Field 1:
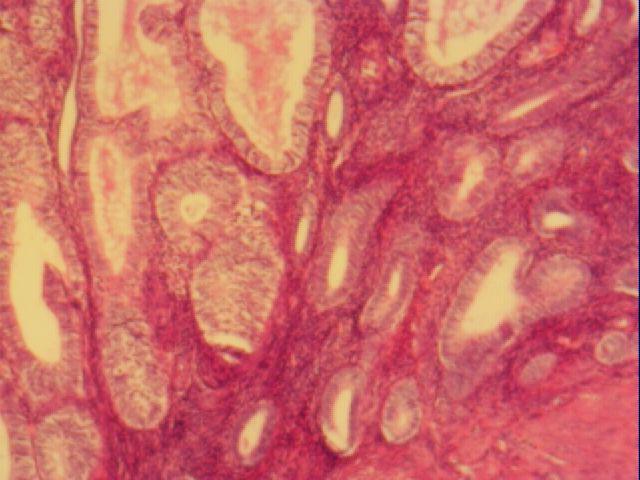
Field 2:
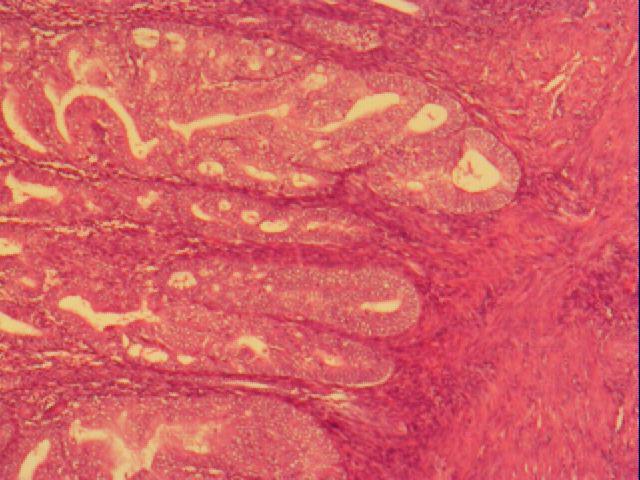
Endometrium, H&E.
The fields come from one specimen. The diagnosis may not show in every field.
The tissue shows adenocarcinoma of the endometrium.